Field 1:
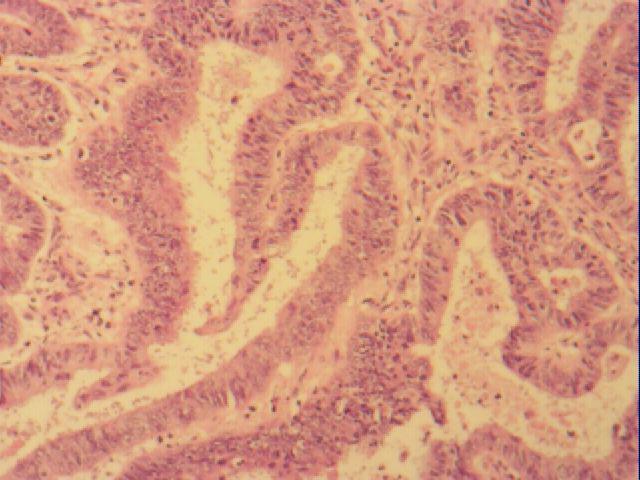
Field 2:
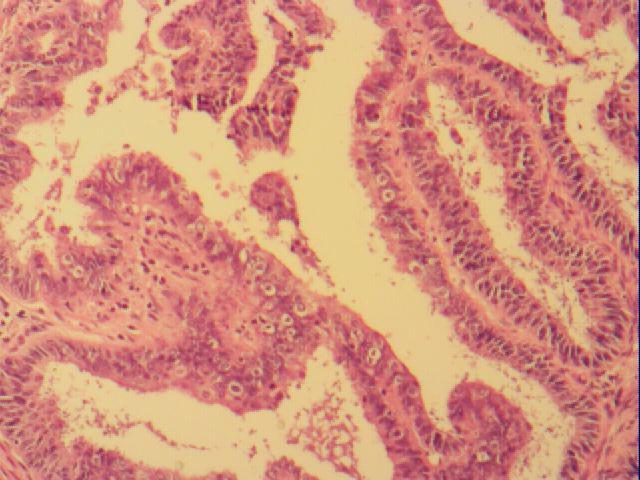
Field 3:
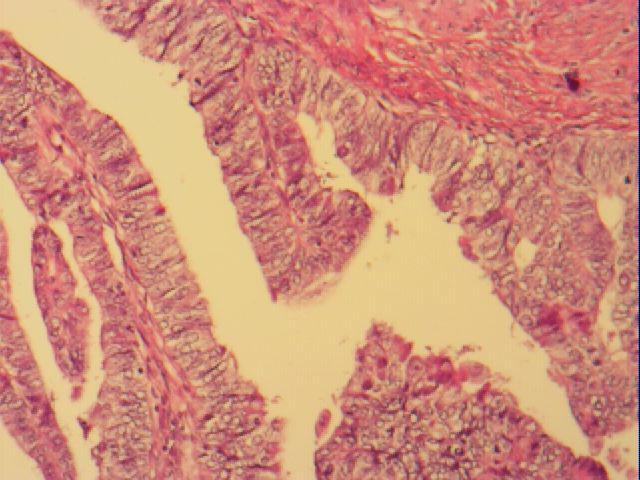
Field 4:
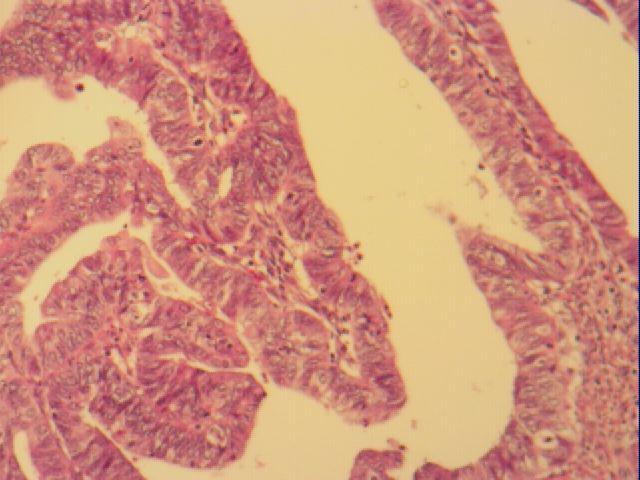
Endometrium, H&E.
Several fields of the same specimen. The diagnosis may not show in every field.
Diagnosis: adenocarcinoma of the endometrium.